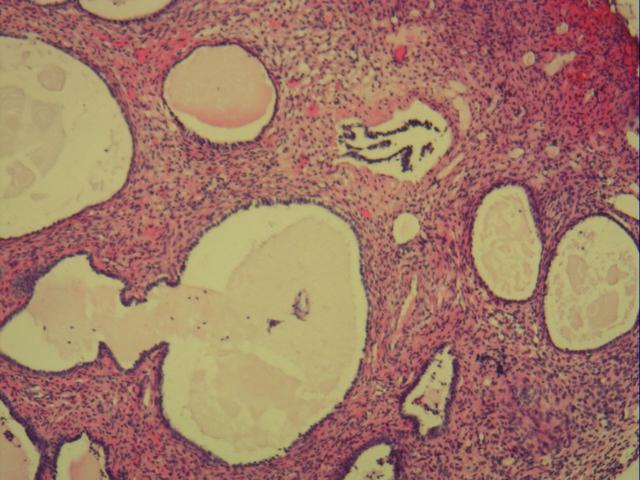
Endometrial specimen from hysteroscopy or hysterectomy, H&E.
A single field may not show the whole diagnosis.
Diagnosis: endometrial polyp.